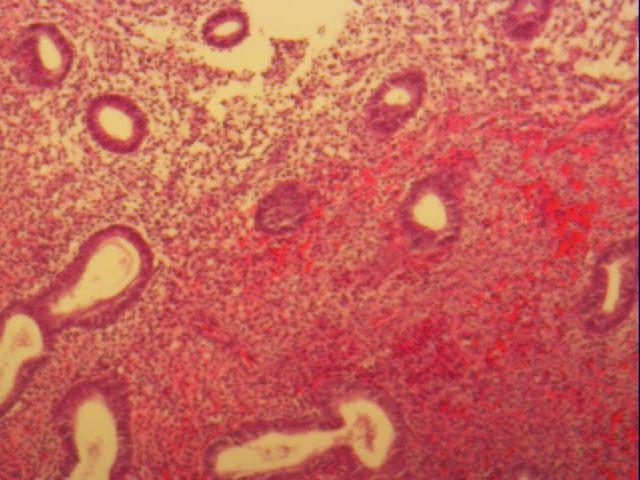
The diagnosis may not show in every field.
Endometrium, H&E.
Diagnosis: proliferative-phase endometrium.